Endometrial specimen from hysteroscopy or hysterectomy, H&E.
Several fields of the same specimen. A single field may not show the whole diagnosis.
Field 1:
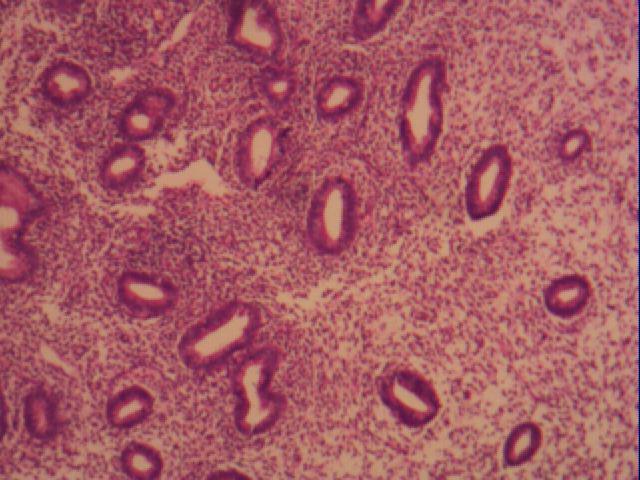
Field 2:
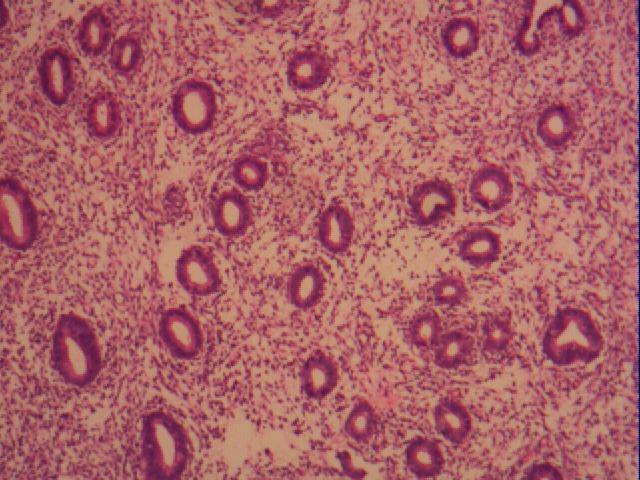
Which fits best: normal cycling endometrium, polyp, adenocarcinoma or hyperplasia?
Normal cycling endometrium.
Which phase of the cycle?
Proliferative.